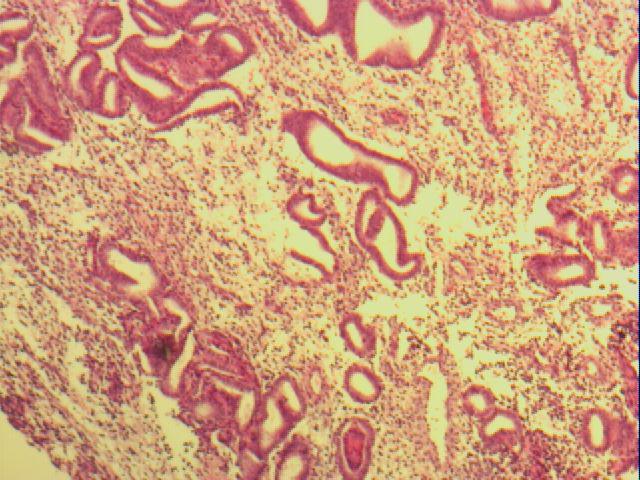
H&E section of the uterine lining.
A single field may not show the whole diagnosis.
Appearances are of normal endometrium, proliferative (follicular) phase.